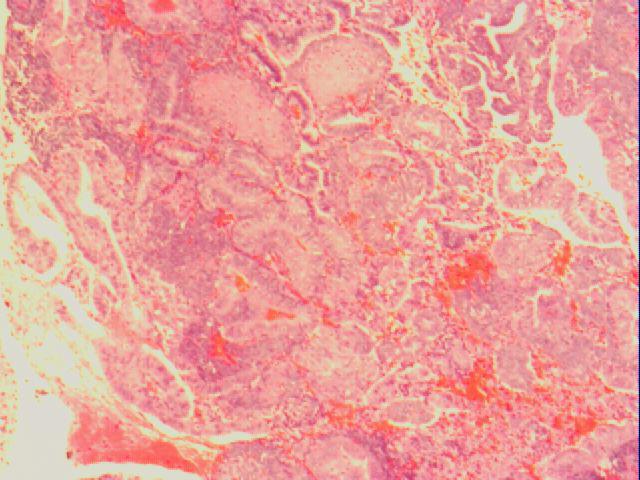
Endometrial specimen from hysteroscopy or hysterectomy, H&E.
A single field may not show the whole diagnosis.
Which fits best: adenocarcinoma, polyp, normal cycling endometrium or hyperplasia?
Hyperplasia.
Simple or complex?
Complex.